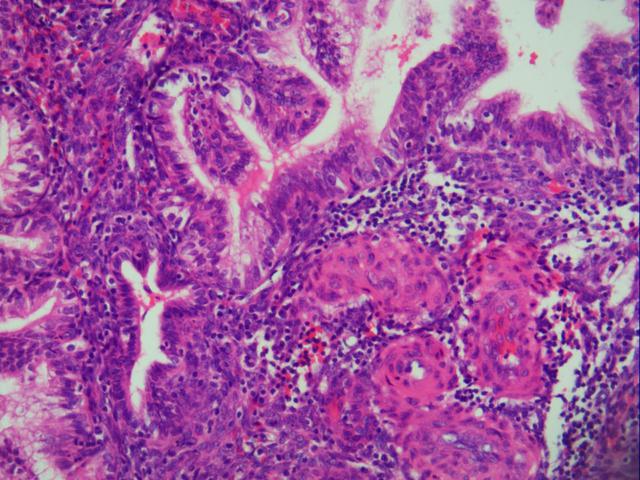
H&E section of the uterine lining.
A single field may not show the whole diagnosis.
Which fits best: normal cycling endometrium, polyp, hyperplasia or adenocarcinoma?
Polyp.